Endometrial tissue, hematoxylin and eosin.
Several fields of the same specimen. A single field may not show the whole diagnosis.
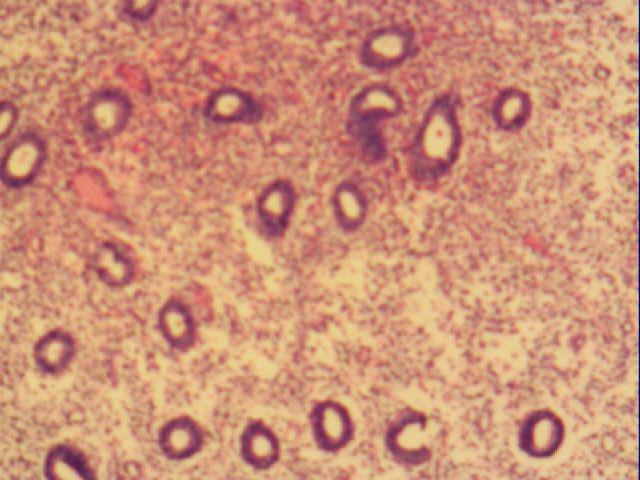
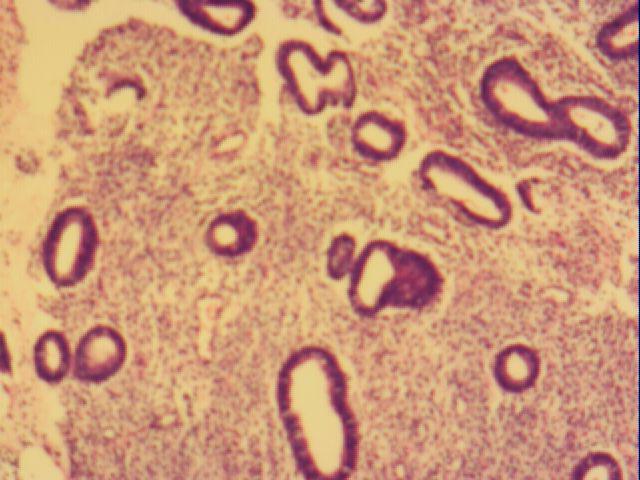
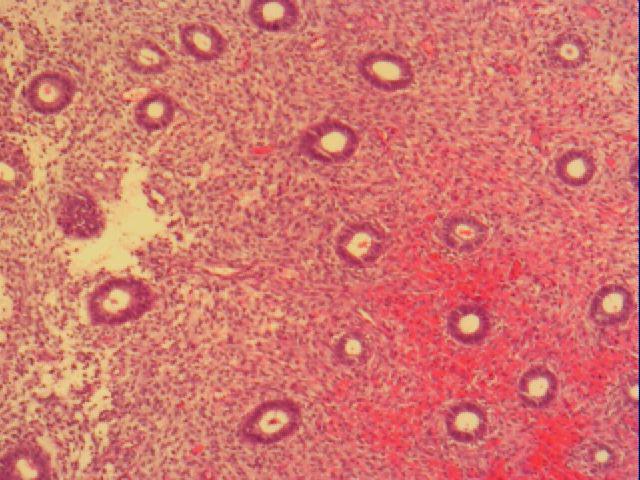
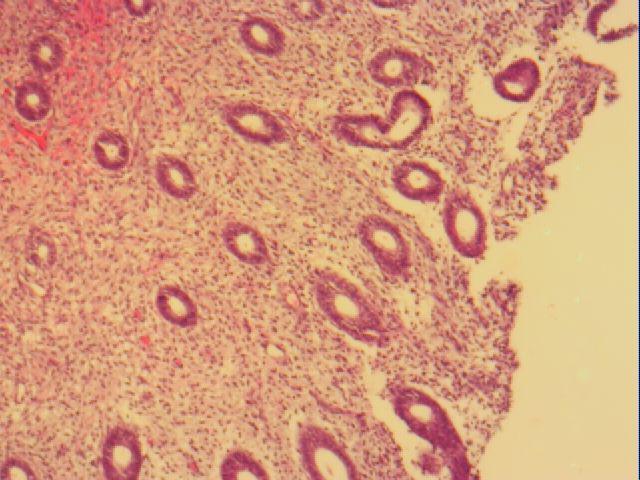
The tissue shows normal endometrium, proliferative (follicular) phase.